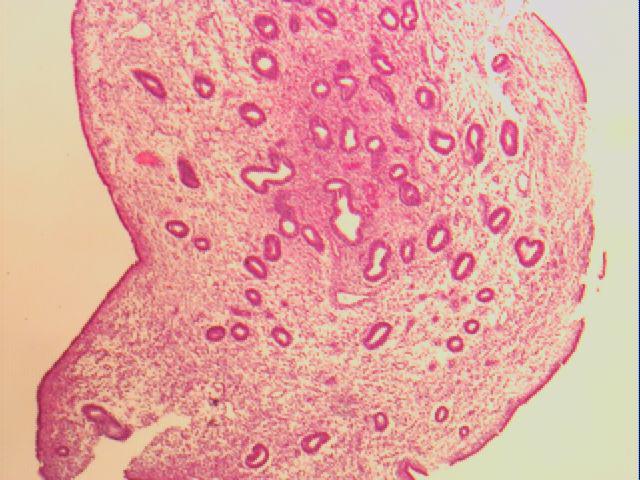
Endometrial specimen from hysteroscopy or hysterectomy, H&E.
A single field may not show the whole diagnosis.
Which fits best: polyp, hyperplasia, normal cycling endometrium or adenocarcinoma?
Normal cycling endometrium.
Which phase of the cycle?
Proliferative.